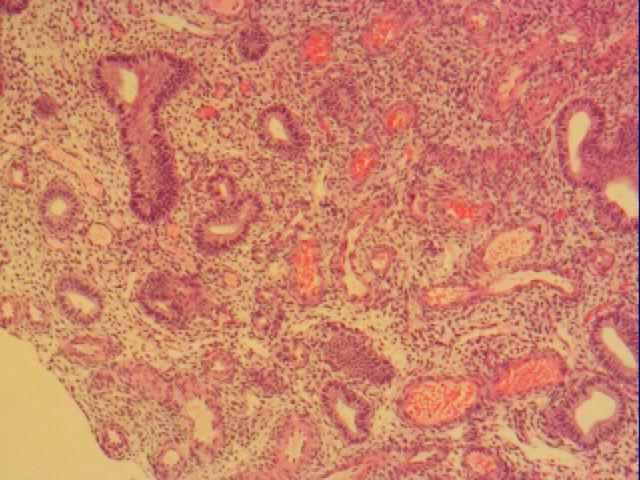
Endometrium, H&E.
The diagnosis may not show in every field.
Diagnosis: endometrial polyp.